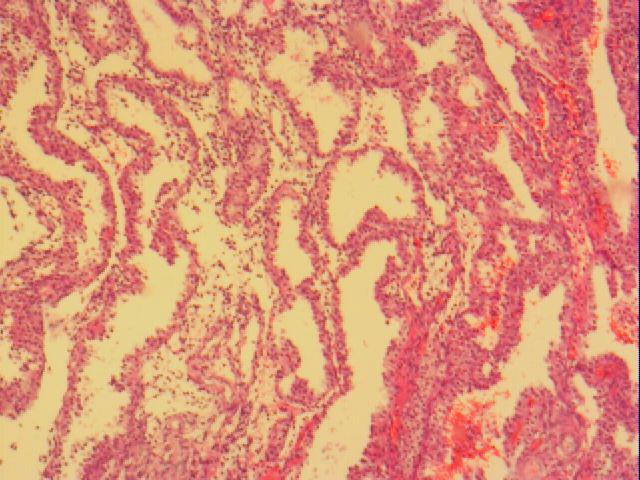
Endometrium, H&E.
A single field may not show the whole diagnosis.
The findings are those of normal endometrium, secretory (luteal) phase.